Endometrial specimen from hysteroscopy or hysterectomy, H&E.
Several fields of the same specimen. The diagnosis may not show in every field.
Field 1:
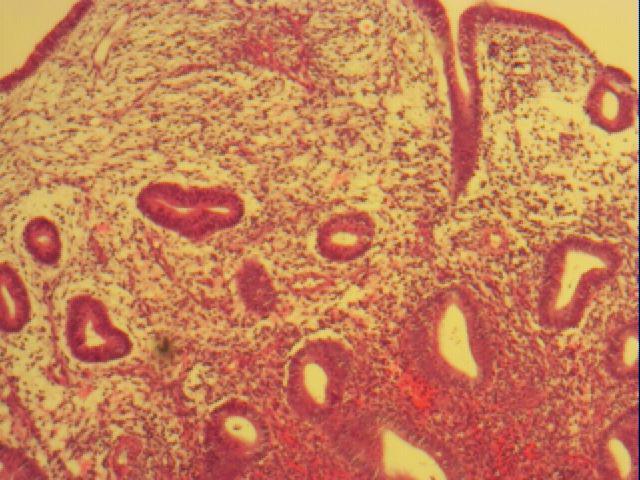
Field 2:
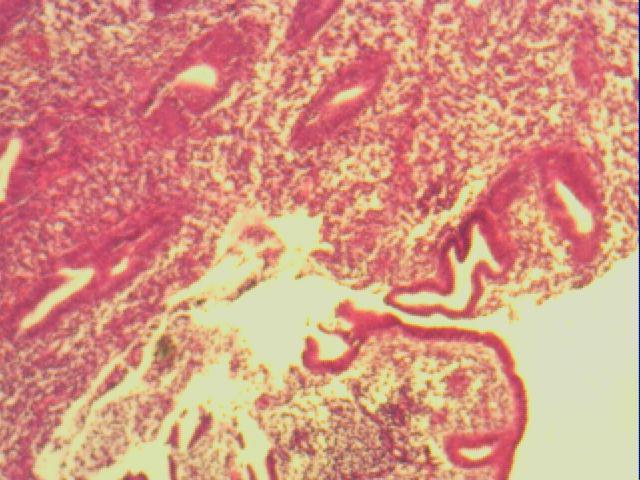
Impression: benign endometrial polyp.